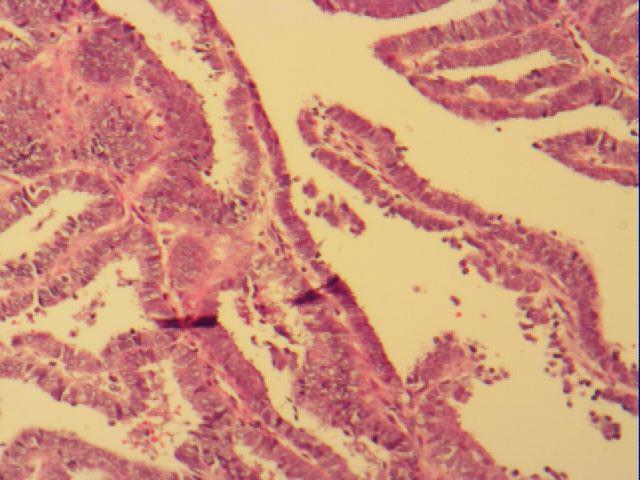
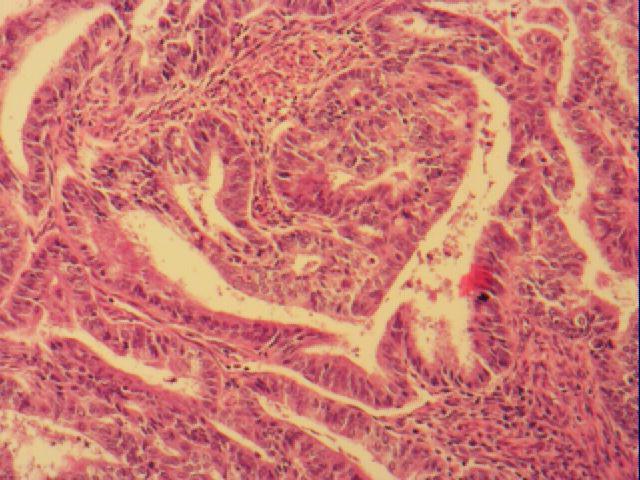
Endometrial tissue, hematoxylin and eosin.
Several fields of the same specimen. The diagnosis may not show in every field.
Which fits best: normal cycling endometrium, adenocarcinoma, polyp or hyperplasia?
Adenocarcinoma.